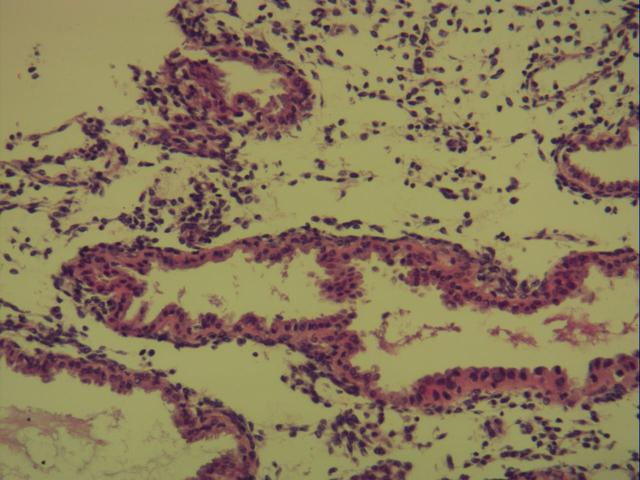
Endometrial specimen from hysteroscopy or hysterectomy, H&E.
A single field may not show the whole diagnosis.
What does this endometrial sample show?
Secretory-phase endometrium.